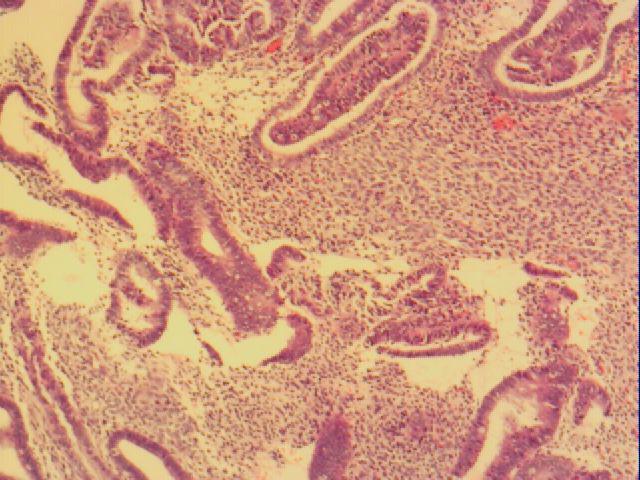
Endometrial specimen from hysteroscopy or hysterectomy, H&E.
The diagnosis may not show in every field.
The tissue shows an endometrial polyp.